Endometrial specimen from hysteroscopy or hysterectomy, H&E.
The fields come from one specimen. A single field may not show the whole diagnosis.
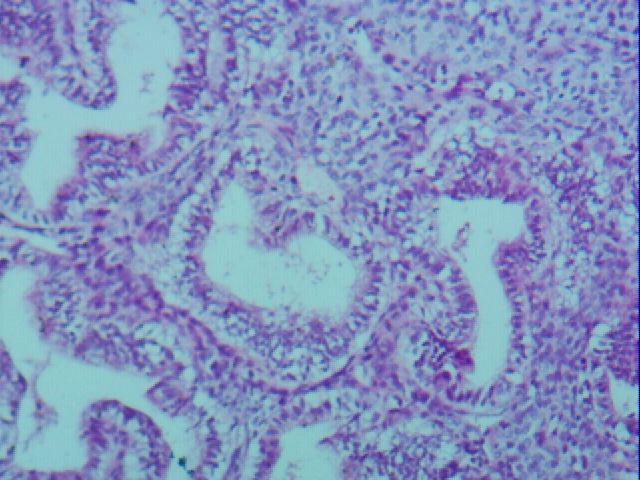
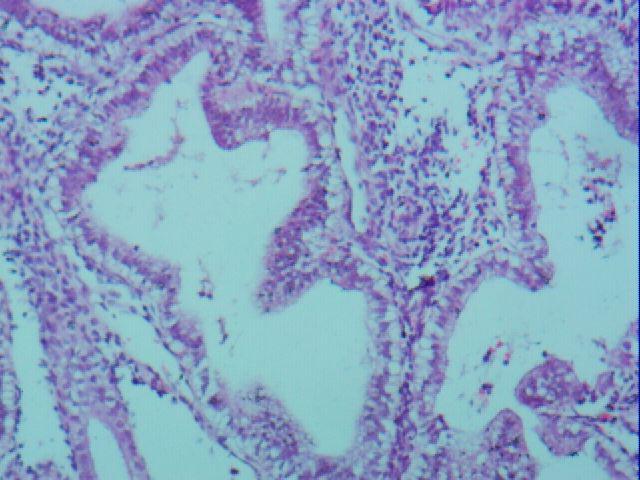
The findings are those of secretory-phase endometrium.